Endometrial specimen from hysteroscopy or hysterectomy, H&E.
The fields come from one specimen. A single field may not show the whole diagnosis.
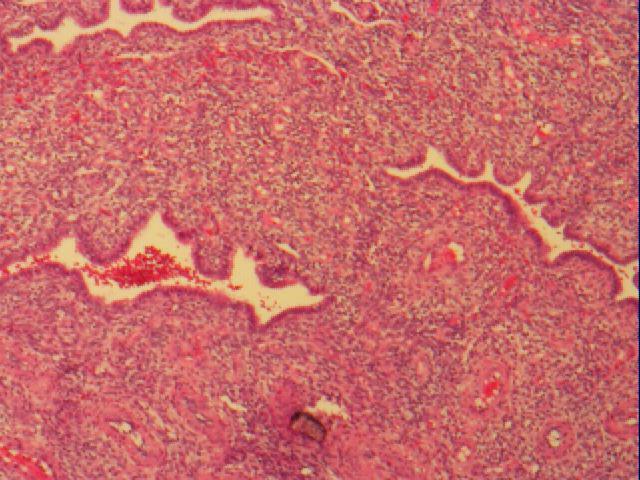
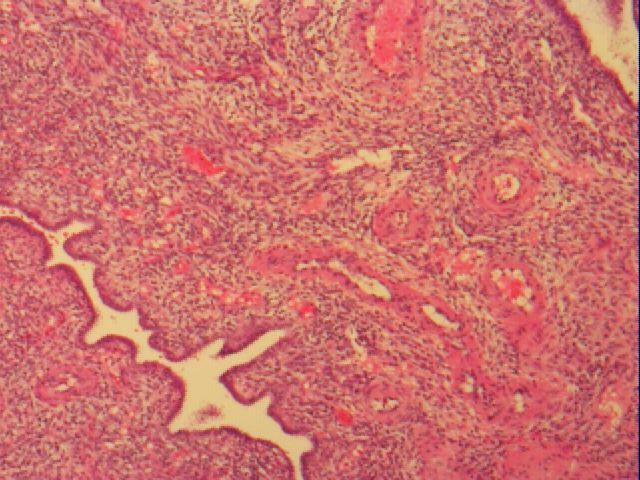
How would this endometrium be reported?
Endometrial polyp.